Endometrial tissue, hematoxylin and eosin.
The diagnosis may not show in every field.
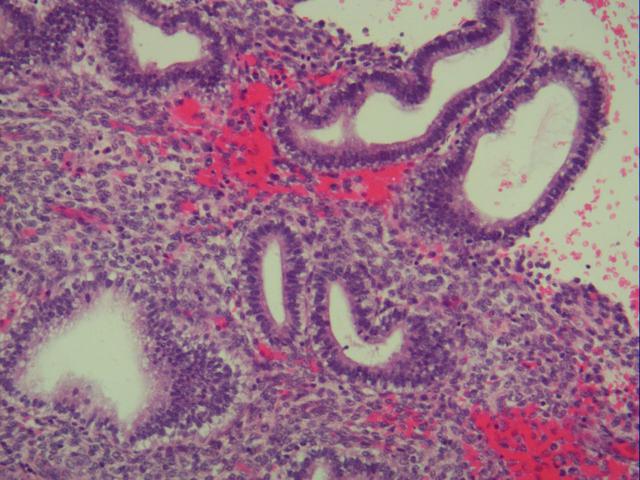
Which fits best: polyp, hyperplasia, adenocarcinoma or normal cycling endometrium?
Normal cycling endometrium.
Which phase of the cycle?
Secretory.